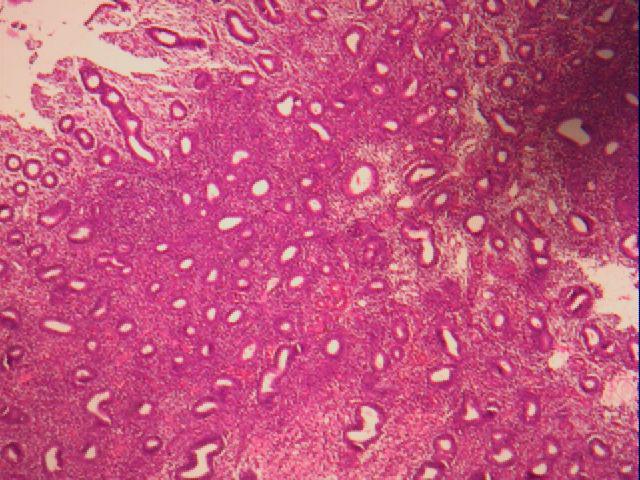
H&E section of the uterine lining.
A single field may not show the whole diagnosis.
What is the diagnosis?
Benign endometrial polyp.